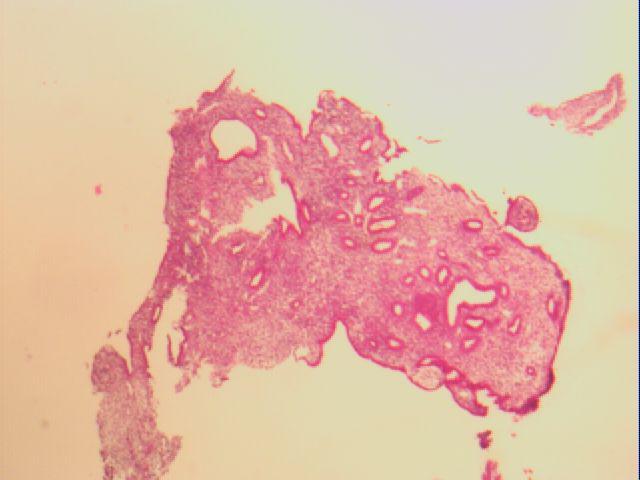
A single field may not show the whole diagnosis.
Endometrial specimen from hysteroscopy or hysterectomy, H&E.
Diagnosis: normal proliferative endometrium.